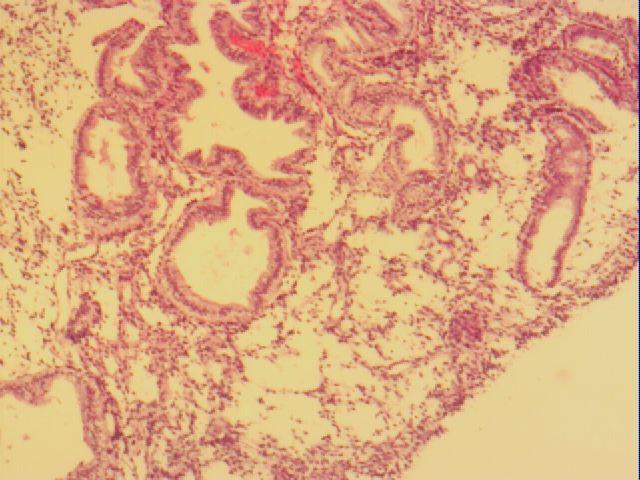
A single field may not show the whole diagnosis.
Endometrial tissue, hematoxylin and eosin.
Diagnosis: secretory-phase endometrium.